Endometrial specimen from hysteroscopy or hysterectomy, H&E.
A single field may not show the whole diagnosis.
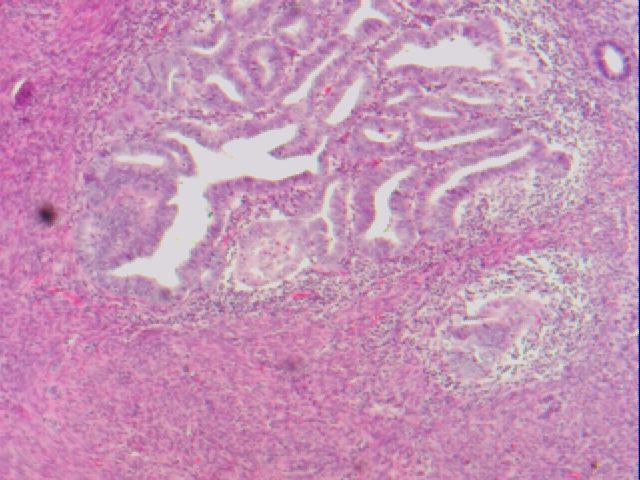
Diagnosis: adenocarcinoma of the endometrium.